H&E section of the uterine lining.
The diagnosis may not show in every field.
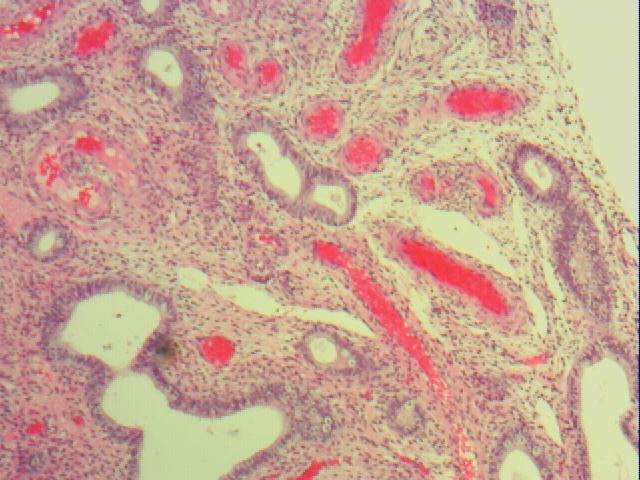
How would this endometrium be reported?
Endometrial polyp.